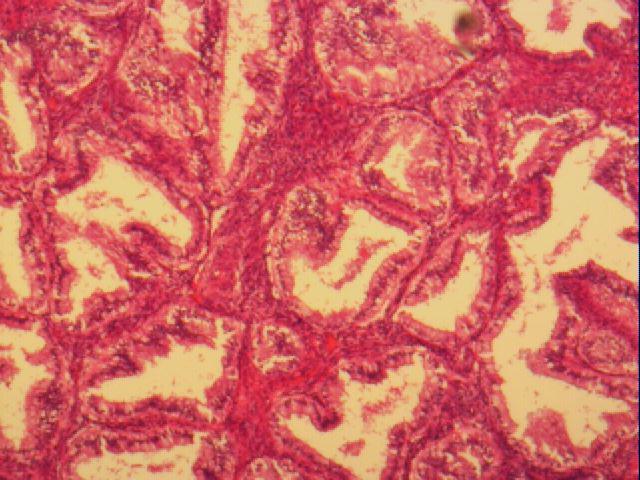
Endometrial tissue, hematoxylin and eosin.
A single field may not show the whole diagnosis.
Diagnosis: secretory-phase endometrium.